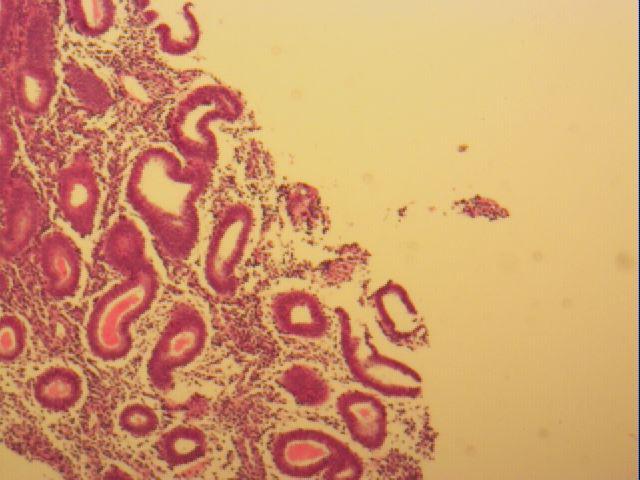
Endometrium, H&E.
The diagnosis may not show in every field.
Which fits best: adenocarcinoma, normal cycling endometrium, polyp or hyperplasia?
Normal cycling endometrium.
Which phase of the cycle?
Proliferative.